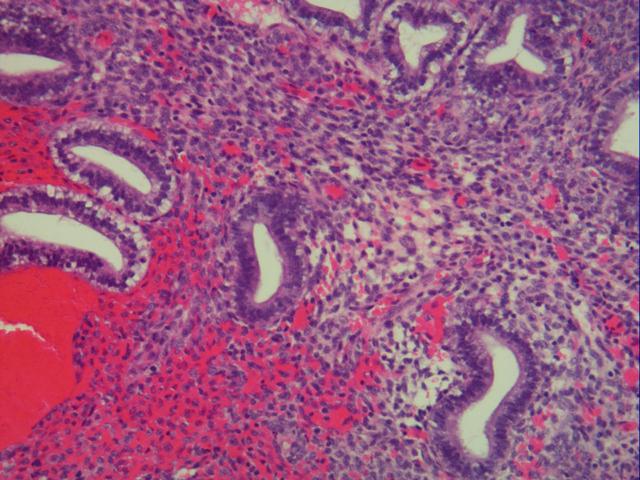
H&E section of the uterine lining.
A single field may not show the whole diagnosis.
Impression: normal secretory endometrium.